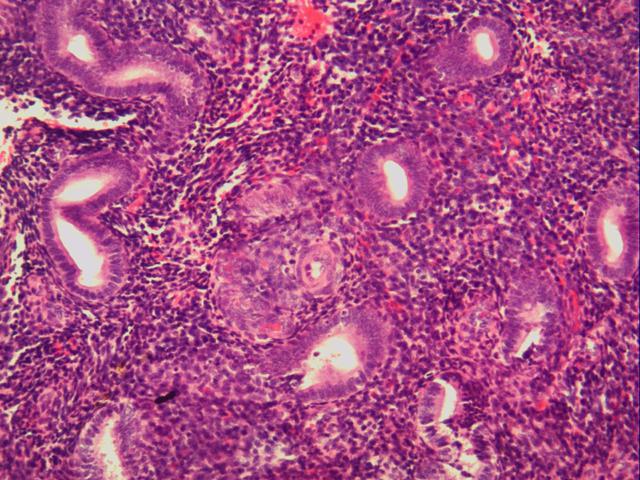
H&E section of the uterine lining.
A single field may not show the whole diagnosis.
The findings are those of an endometrial polyp.